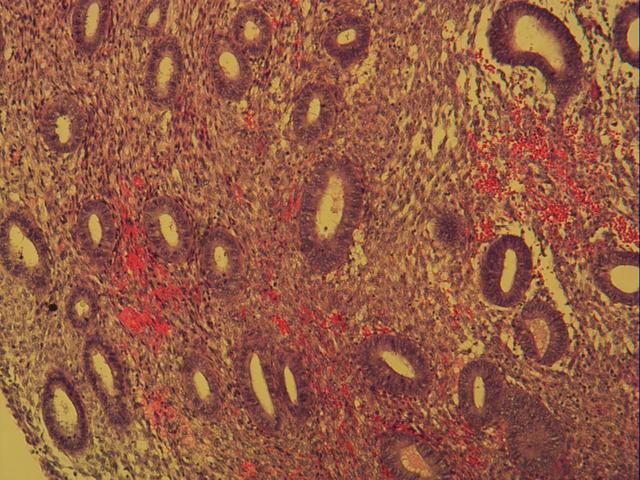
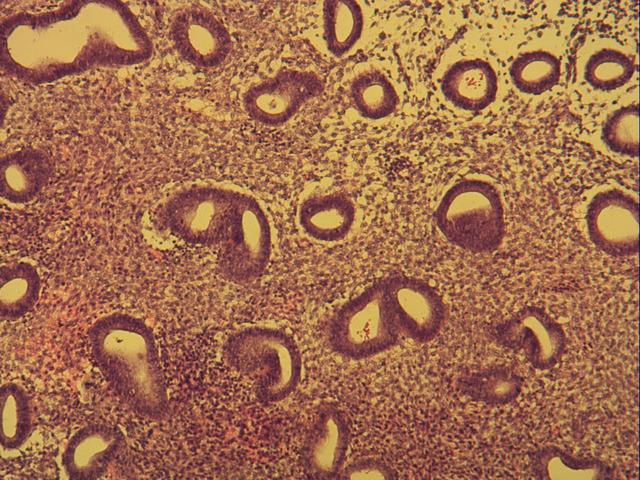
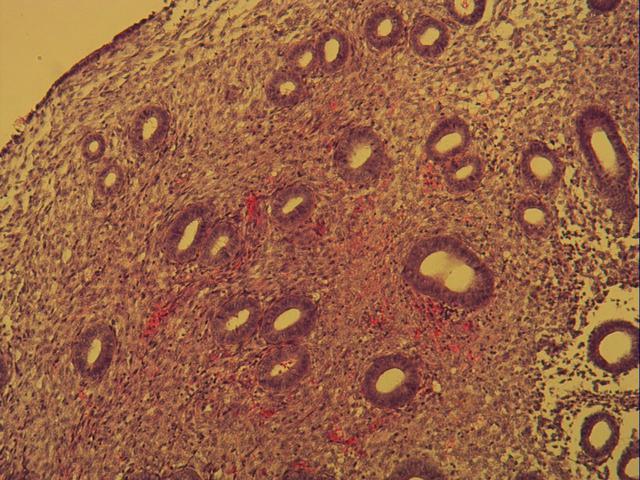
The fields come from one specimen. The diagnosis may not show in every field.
Endometrial tissue, hematoxylin and eosin.
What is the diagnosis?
Proliferative-phase endometrium.